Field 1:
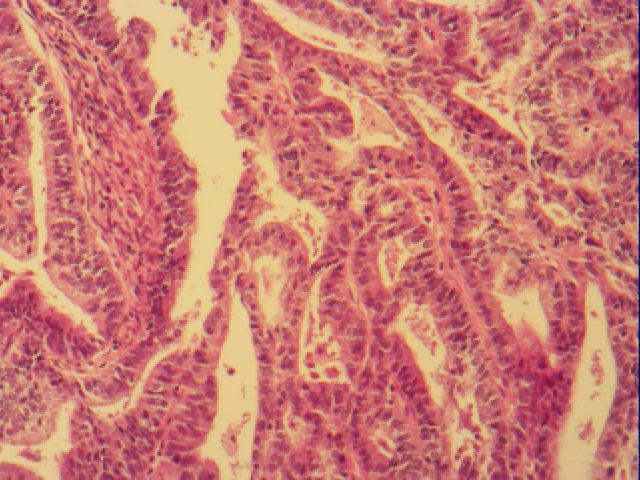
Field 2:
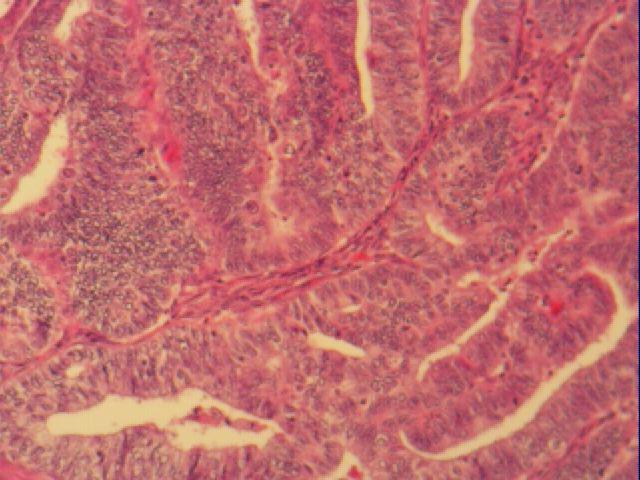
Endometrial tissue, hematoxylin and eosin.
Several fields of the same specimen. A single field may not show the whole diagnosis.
Impression: adenocarcinoma of the endometrium.